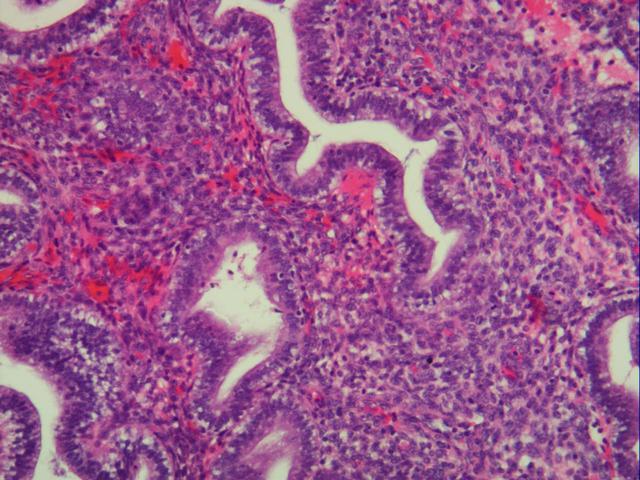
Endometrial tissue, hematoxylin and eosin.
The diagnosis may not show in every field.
The tissue shows secretory-phase endometrium.